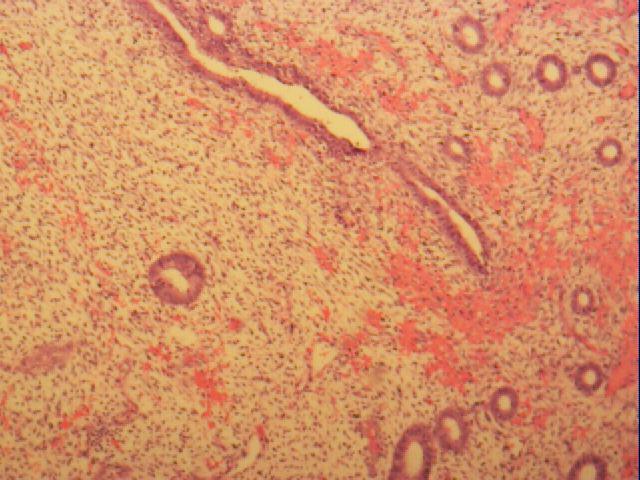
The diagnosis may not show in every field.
H&E section of the uterine lining.
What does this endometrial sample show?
Proliferative-phase endometrium.